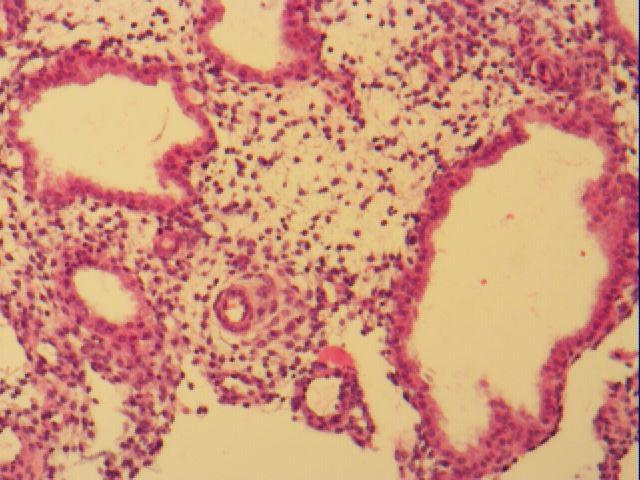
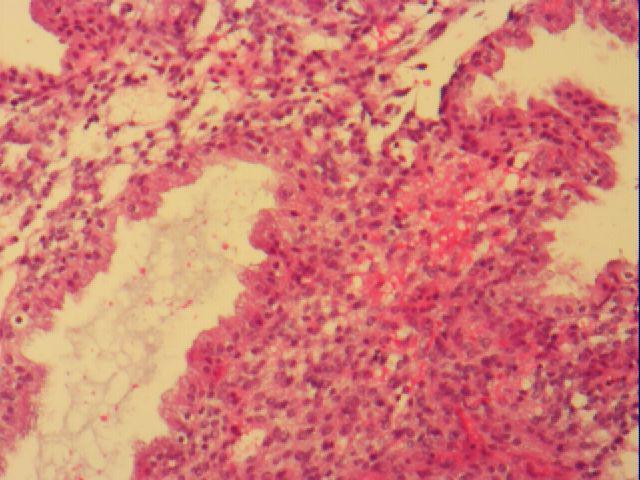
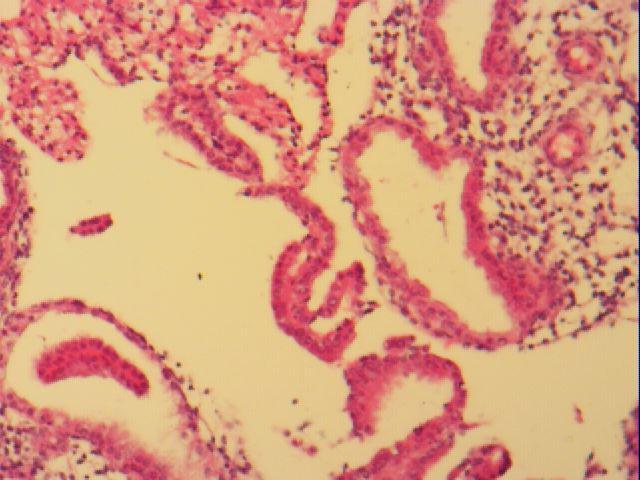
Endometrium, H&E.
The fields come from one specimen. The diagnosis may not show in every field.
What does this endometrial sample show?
Secretory-phase endometrium.